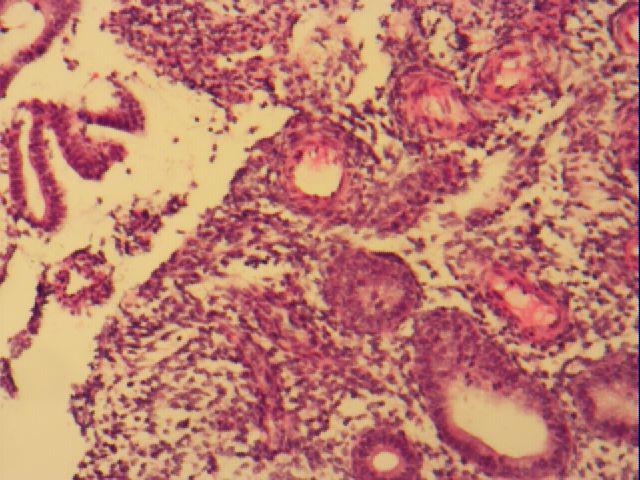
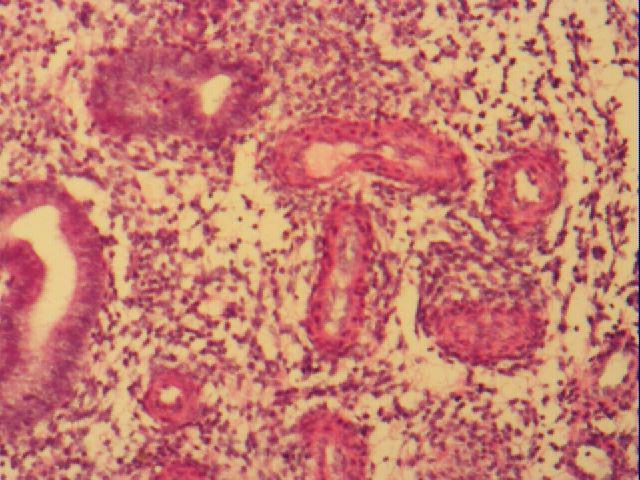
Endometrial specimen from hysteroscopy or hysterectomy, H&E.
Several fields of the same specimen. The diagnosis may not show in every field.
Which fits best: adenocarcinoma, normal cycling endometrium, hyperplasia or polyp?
Polyp.